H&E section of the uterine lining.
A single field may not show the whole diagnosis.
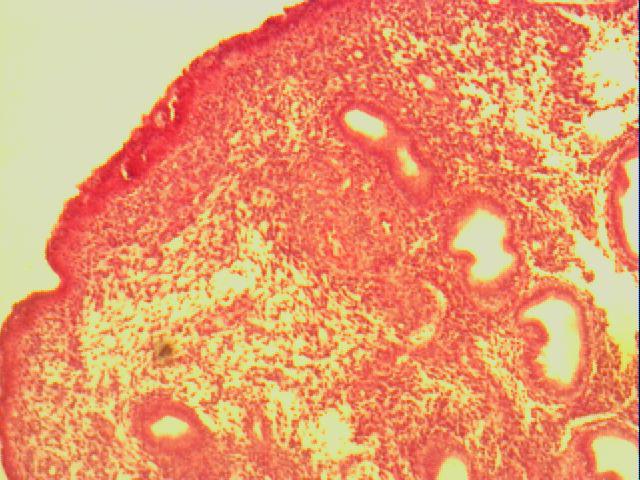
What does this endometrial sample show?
Endometrial polyp.